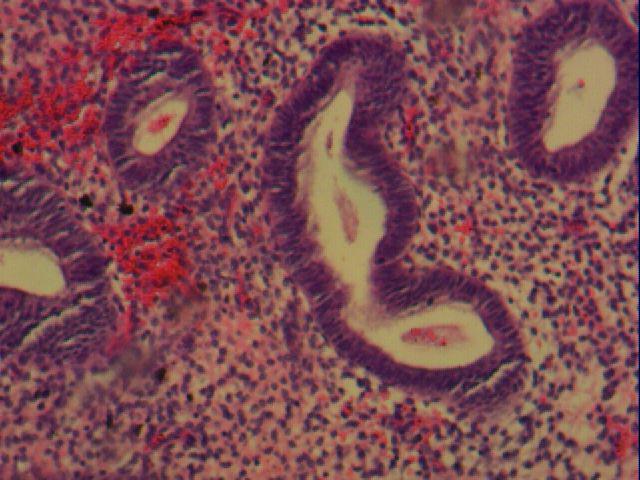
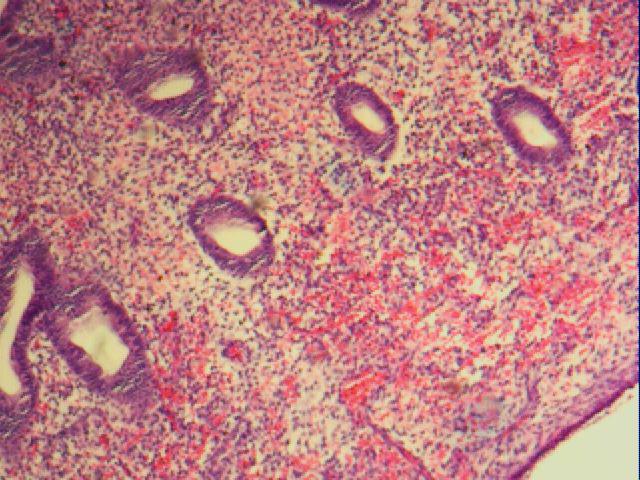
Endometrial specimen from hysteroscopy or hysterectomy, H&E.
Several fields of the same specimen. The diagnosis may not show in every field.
Diagnosis: proliferative-phase endometrium.